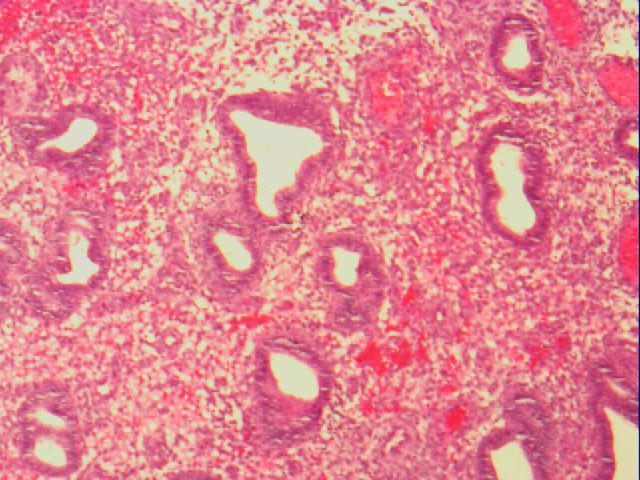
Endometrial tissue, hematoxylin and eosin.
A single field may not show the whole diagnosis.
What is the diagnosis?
Endometrial polyp.